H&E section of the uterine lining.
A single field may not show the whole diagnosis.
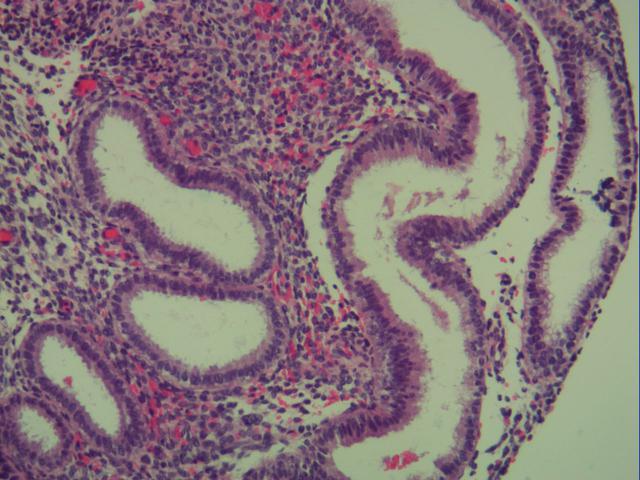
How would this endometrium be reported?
Secretory-phase endometrium.